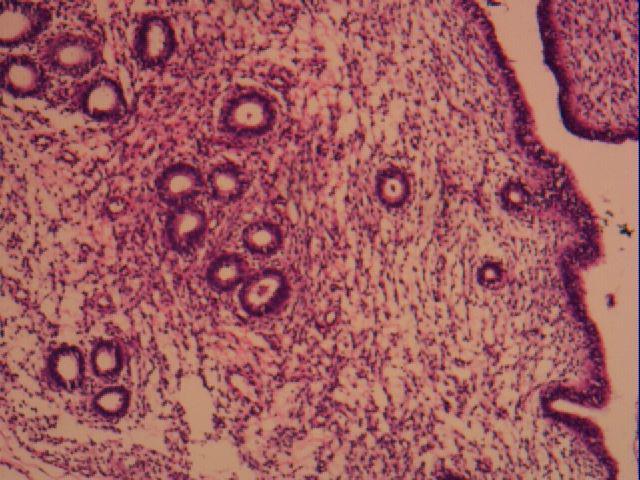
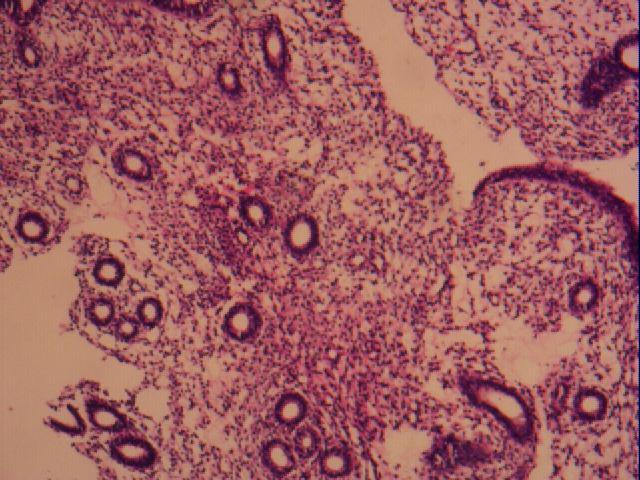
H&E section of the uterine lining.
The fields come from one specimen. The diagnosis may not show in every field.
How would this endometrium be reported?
Normal proliferative endometrium.